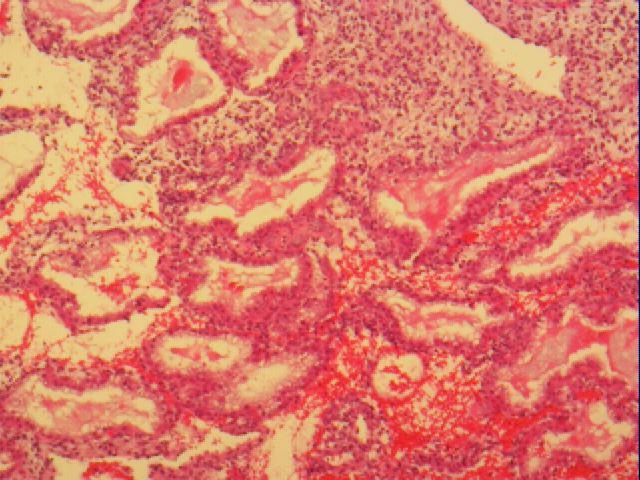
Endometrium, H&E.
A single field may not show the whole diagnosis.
Diagnosis: normal endometrium, secretory (luteal) phase.